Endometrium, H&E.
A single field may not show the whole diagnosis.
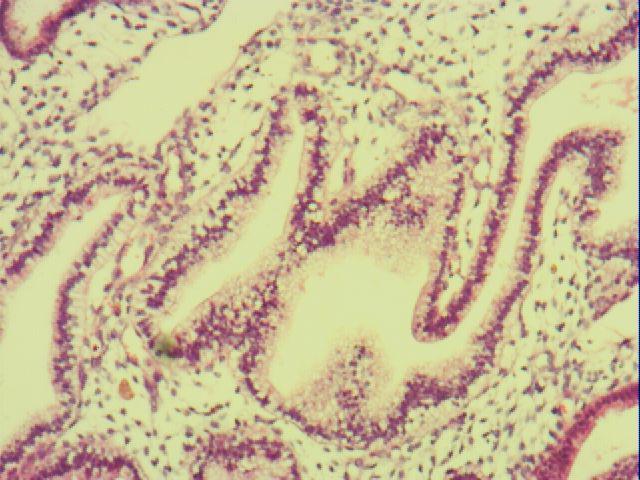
The findings are those of secretory-phase endometrium.